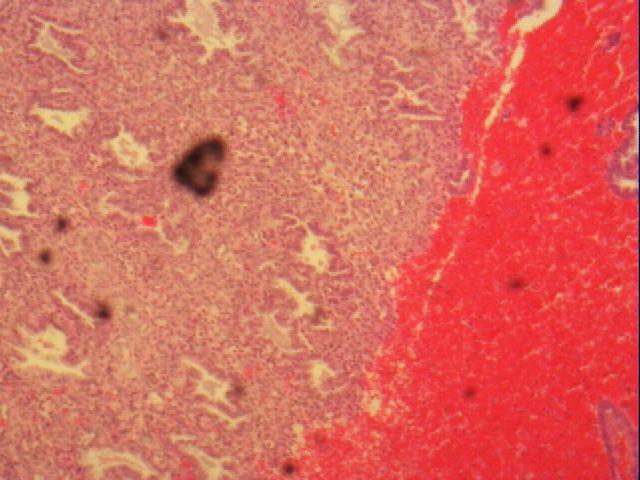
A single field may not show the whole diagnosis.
Endometrial specimen from hysteroscopy or hysterectomy, H&E.
The tissue shows normal secretory endometrium.